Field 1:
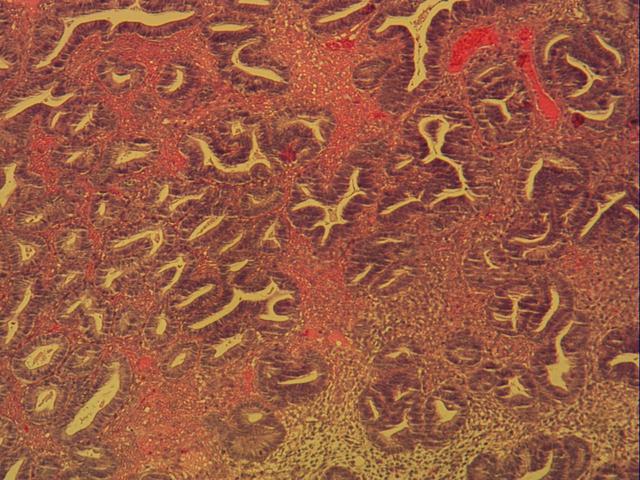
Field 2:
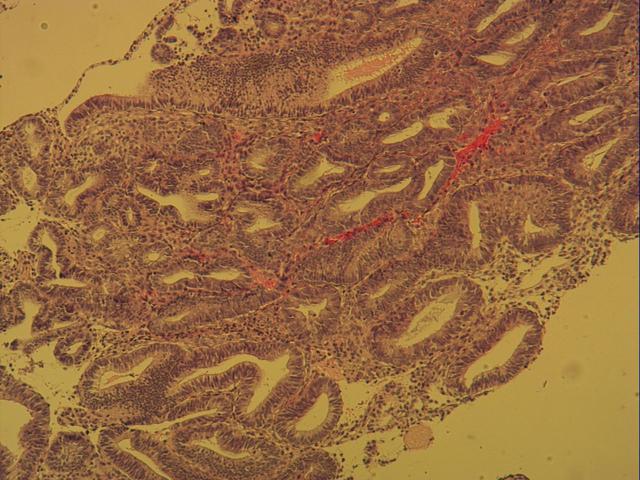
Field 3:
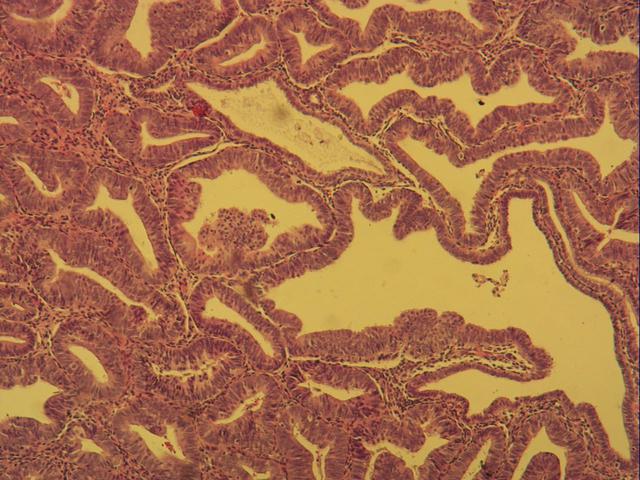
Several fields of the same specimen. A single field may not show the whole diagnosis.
H&E section of the uterine lining.
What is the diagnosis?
Endometrial hyperplasia, complex pattern.